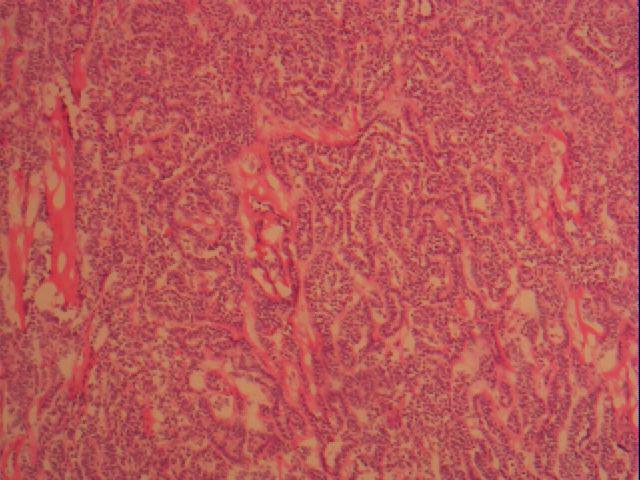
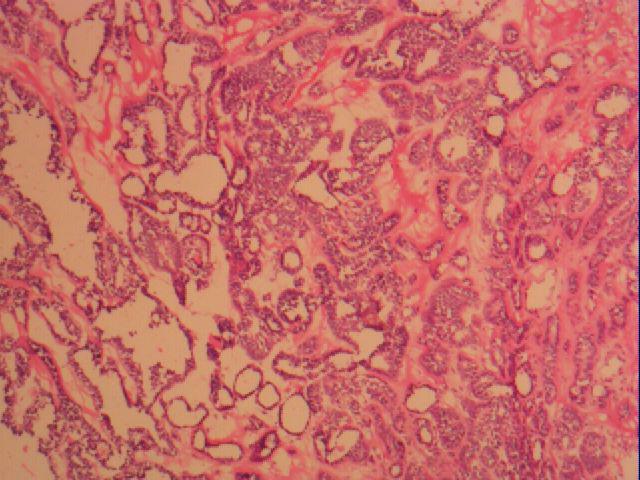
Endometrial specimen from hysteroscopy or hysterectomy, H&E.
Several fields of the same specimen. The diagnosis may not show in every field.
Diagnosis: endometrial adenocarcinoma.